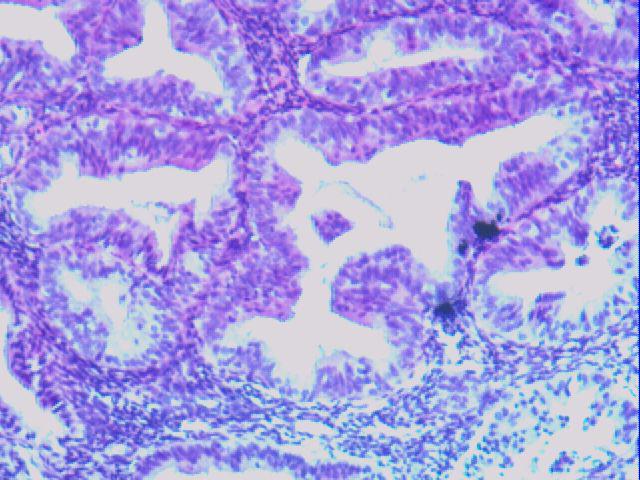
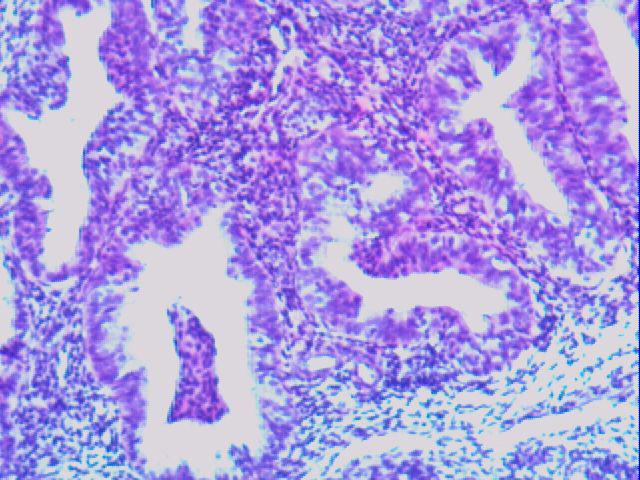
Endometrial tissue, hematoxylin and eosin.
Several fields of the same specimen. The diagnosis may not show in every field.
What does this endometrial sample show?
Endometrial hyperplasia, complex pattern.